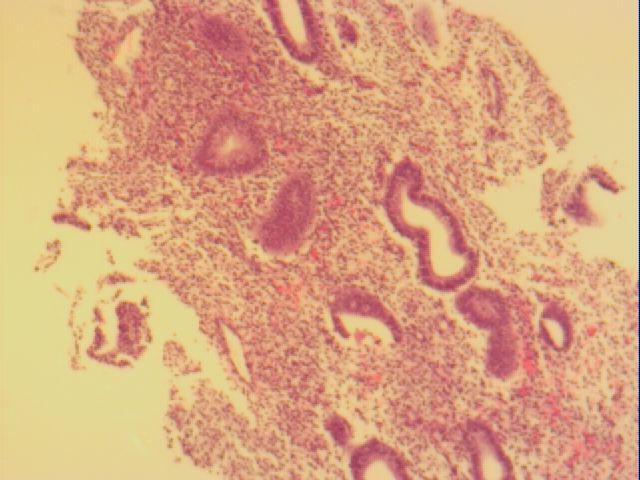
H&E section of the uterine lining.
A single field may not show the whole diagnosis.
The findings are those of an endometrial polyp.